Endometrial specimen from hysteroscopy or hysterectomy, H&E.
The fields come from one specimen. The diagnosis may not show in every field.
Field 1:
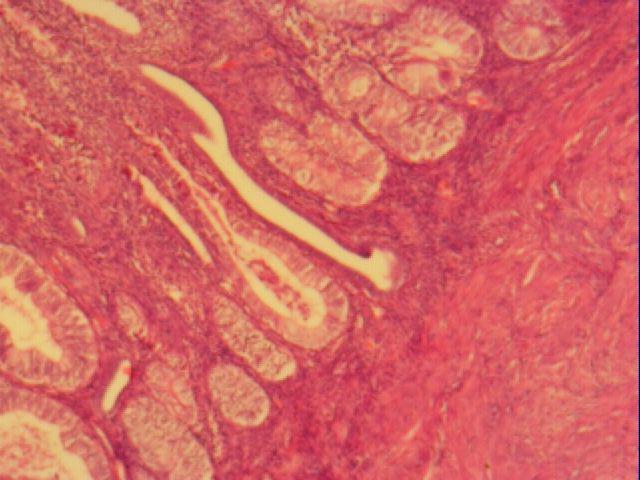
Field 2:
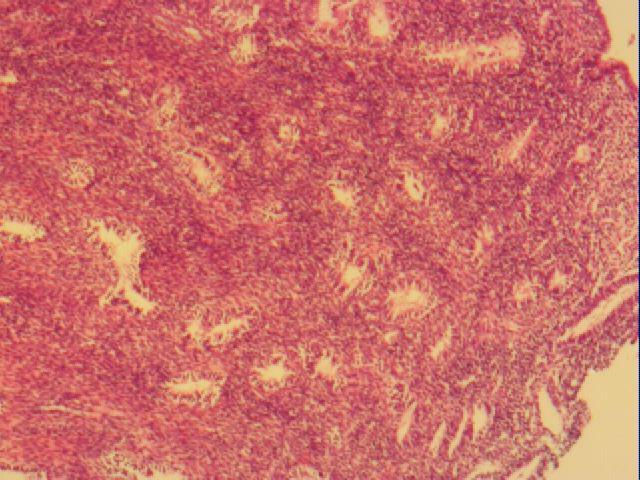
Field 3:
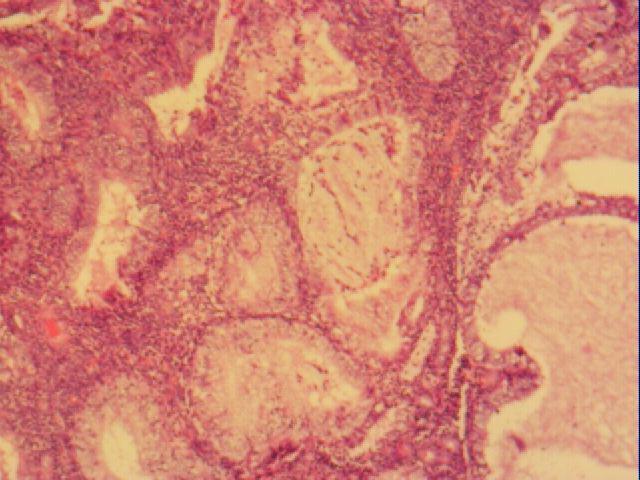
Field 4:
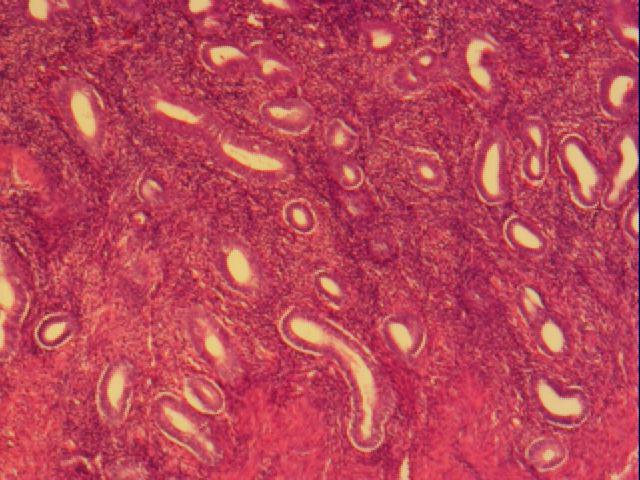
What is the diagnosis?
Adenocarcinoma of the endometrium.